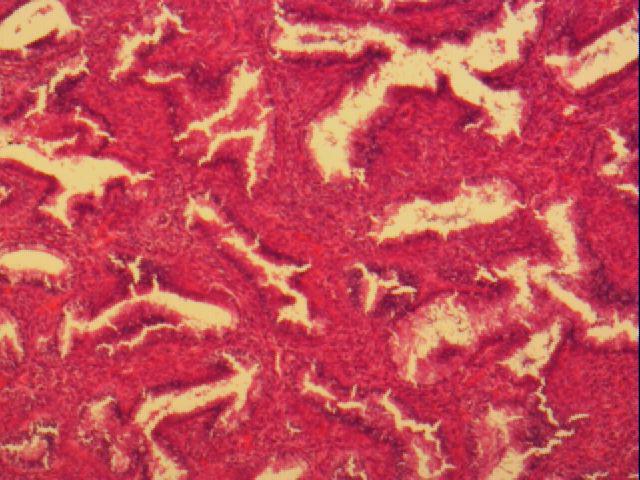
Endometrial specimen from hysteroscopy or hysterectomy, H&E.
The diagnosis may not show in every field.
The findings are those of normal endometrium, secretory (luteal) phase.